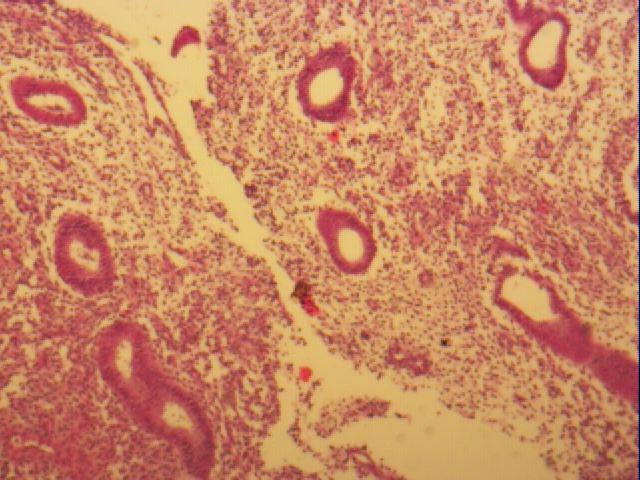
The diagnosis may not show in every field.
H&E section of the uterine lining.
Diagnosis: normal endometrium, proliferative (follicular) phase.